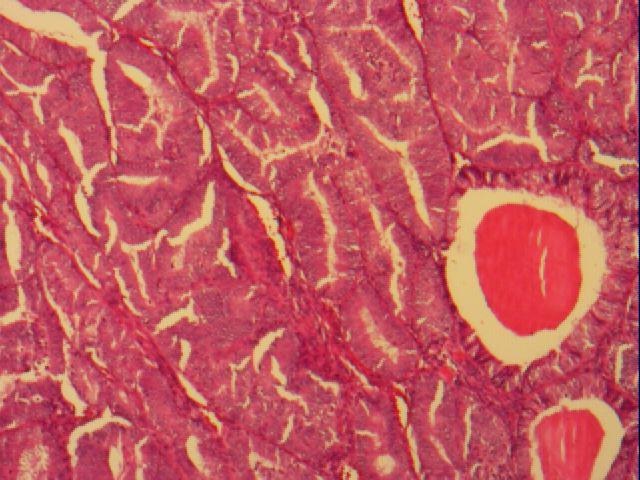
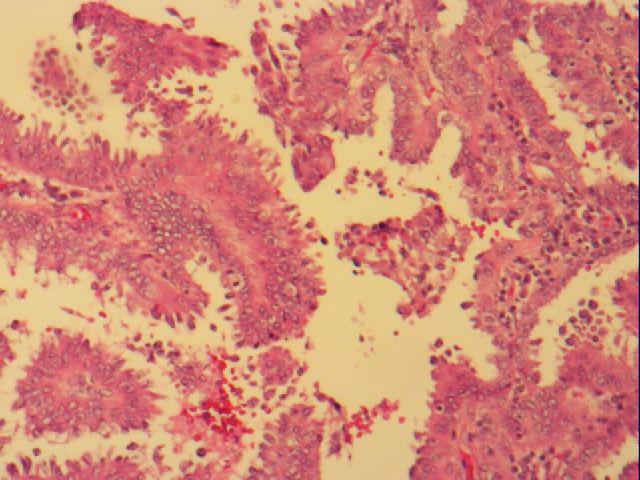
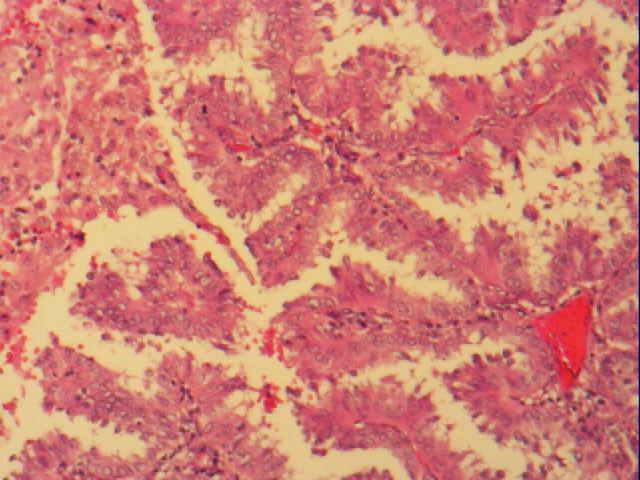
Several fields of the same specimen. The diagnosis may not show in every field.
Endometrium, H&E.
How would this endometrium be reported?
Endometrial adenocarcinoma.